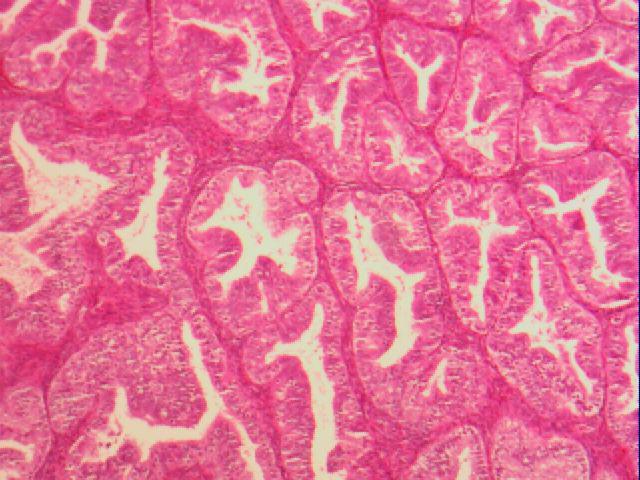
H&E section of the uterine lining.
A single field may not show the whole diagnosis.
Impression: endometrial hyperplasia, complex pattern.